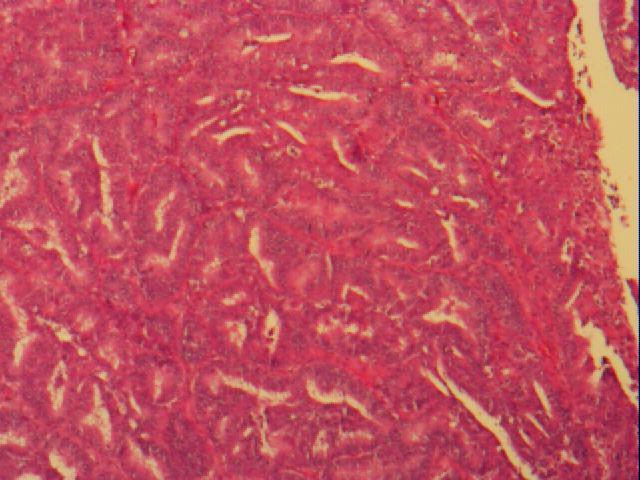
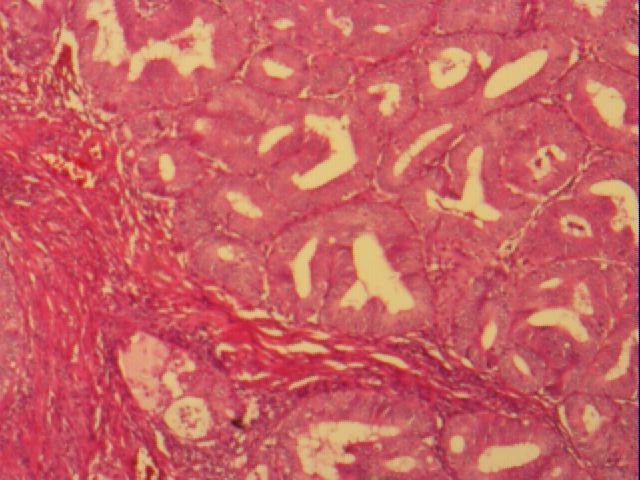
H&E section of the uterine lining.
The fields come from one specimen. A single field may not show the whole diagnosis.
Appearances are of adenocarcinoma of the endometrium.